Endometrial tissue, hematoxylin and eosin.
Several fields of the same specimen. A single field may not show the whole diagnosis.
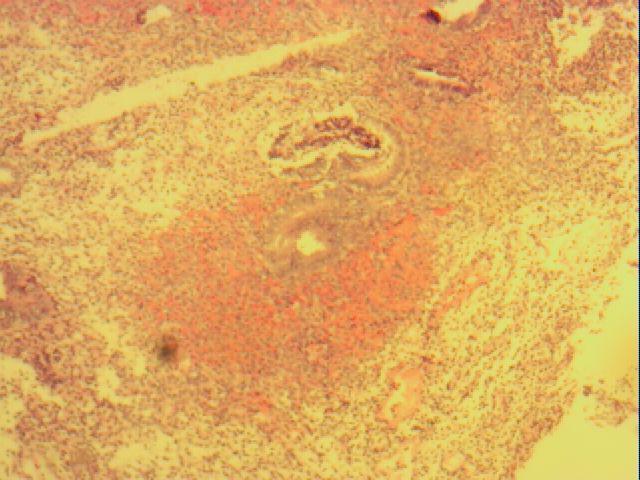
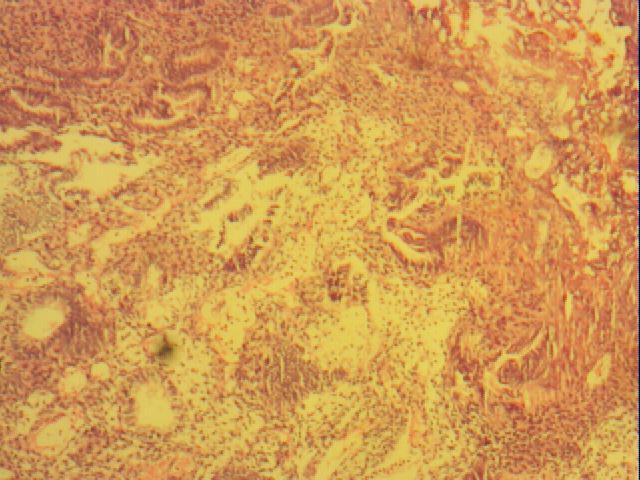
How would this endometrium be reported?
Endometrial polyp.